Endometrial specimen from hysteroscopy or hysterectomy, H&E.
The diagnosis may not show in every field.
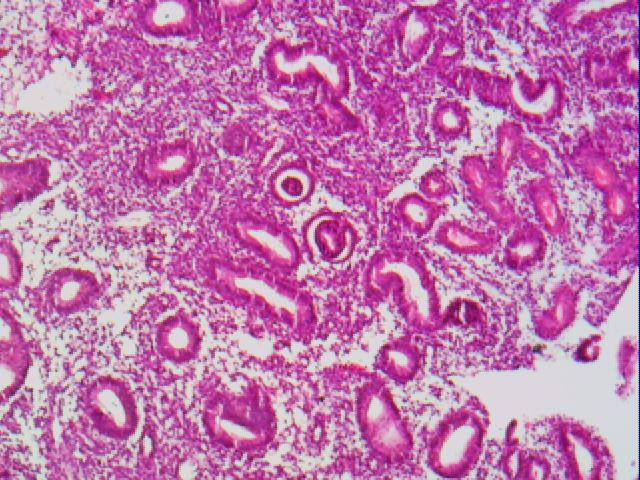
The findings are those of a benign endometrial polyp.